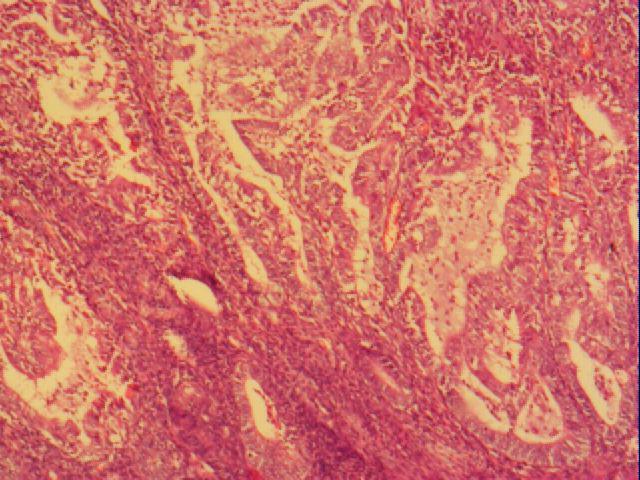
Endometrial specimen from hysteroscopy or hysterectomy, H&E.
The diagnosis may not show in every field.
Impression: endometrial adenocarcinoma.